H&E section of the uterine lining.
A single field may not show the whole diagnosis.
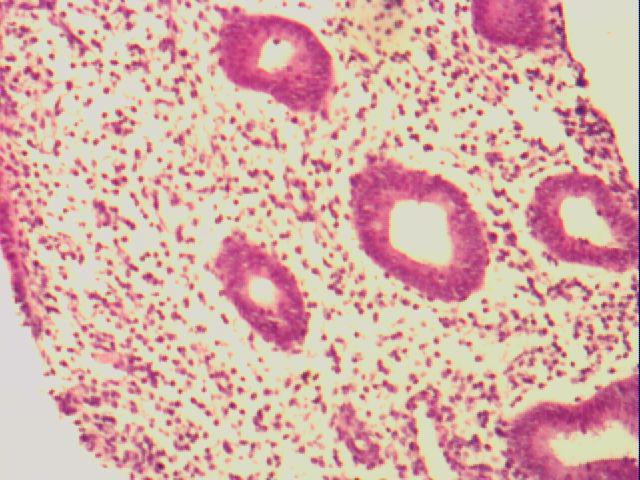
Impression: proliferative-phase endometrium.